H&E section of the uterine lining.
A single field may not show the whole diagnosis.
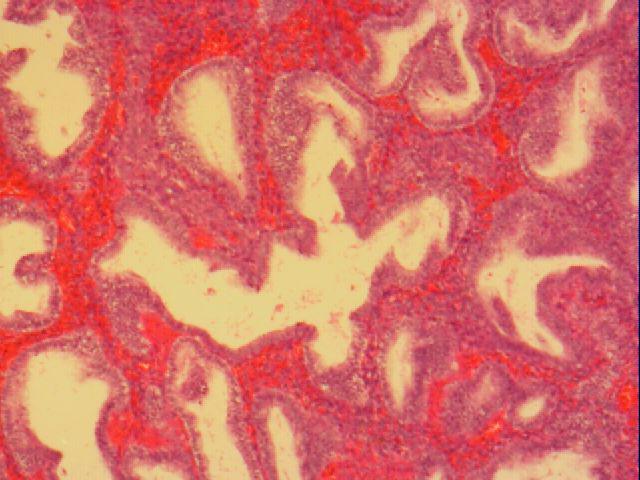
Diagnosis: secretory-phase endometrium.